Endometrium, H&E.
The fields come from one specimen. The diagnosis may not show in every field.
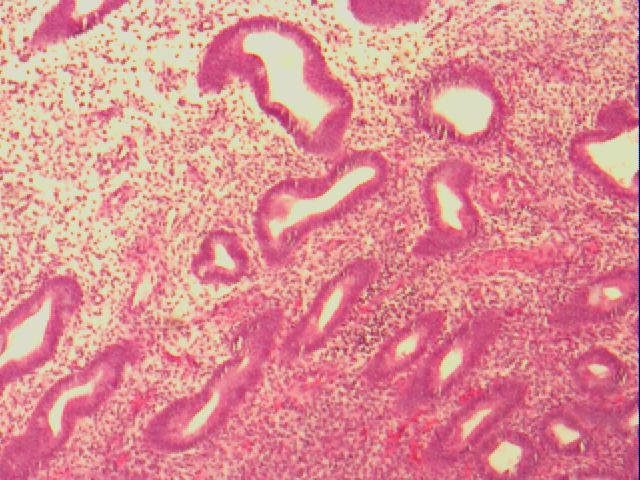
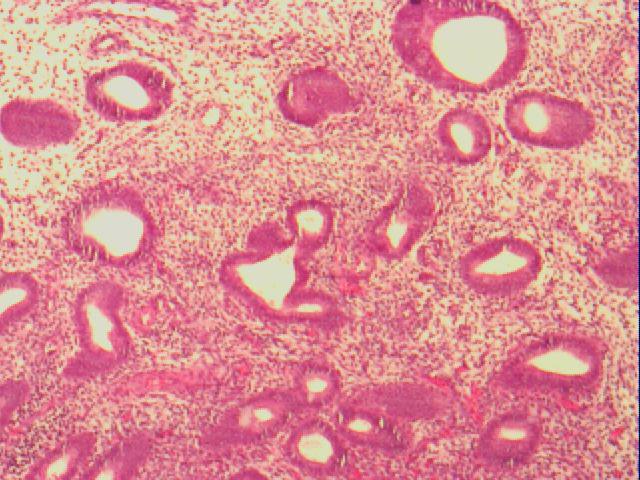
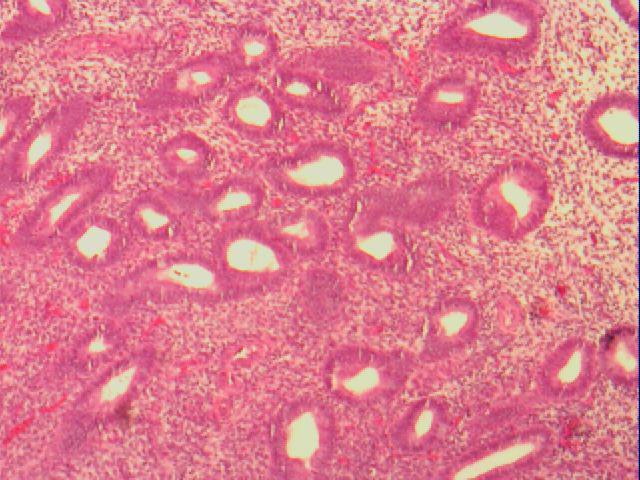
Impression: endometrial polyp.